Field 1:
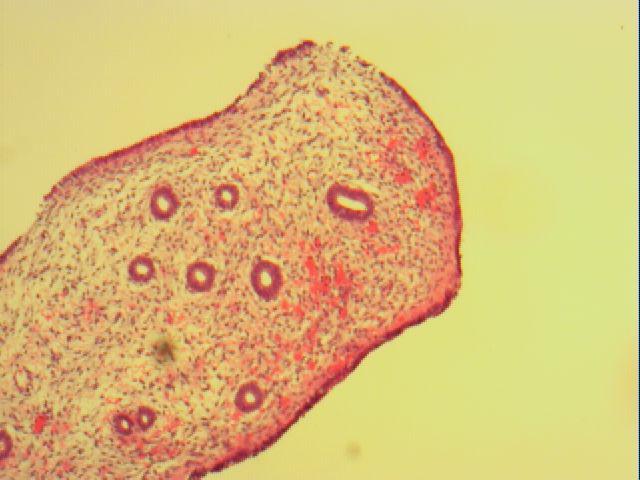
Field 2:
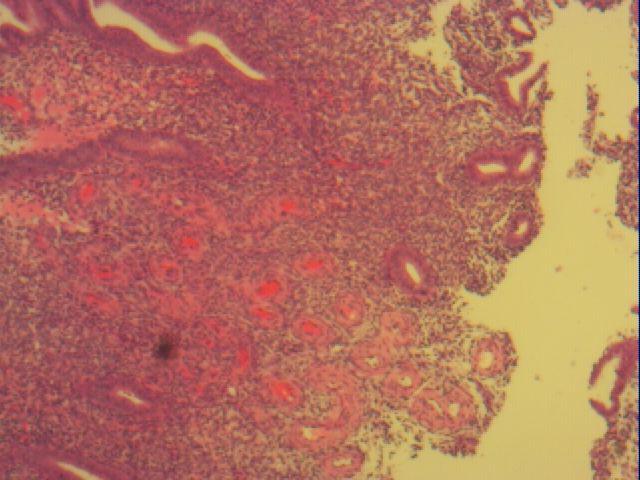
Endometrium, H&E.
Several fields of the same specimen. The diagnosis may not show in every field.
The findings are those of an endometrial polyp.